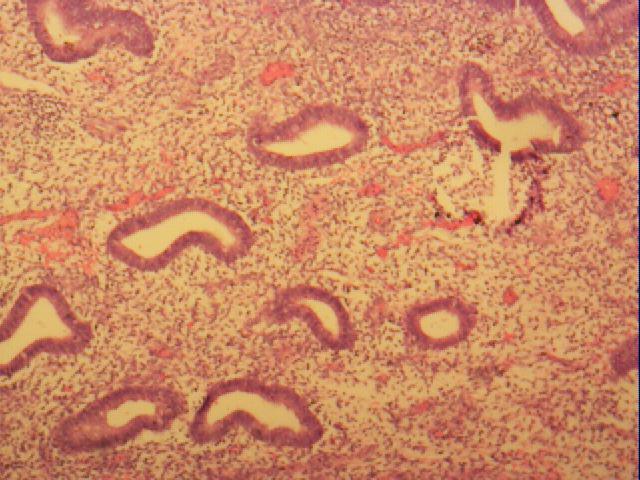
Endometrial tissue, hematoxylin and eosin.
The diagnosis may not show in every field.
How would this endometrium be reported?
Proliferative-phase endometrium.